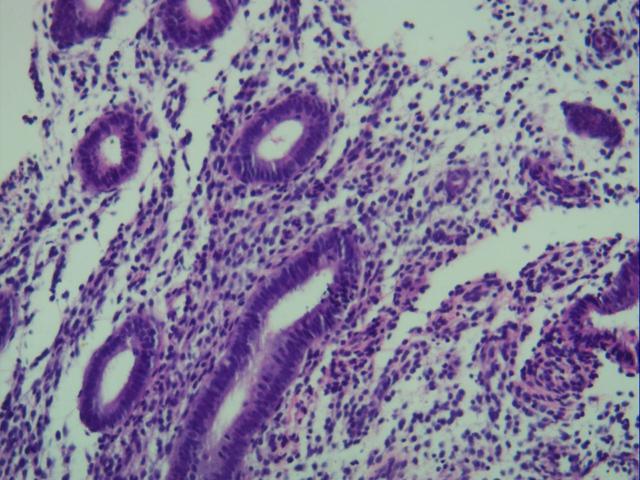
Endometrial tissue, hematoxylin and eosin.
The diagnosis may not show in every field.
Impression: normal endometrium, proliferative (follicular) phase.